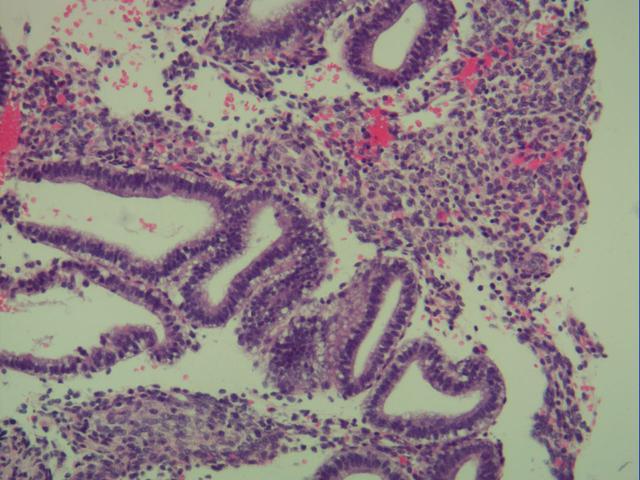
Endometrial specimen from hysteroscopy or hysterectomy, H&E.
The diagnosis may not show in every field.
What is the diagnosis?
Secretory-phase endometrium.